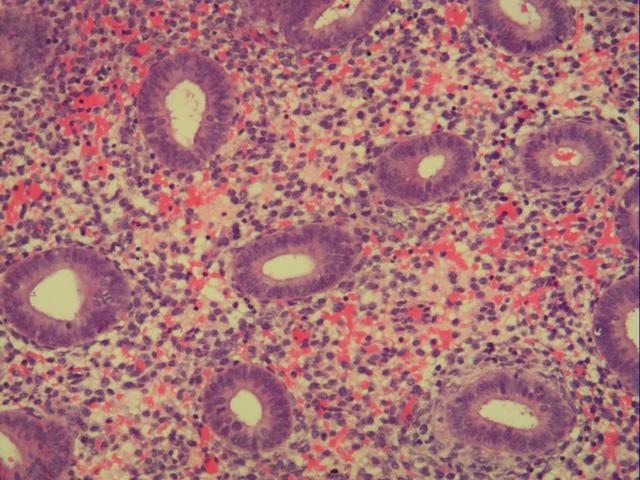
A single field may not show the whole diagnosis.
H&E section of the uterine lining.
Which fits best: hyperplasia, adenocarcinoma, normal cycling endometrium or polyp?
Normal cycling endometrium.
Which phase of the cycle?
Proliferative.